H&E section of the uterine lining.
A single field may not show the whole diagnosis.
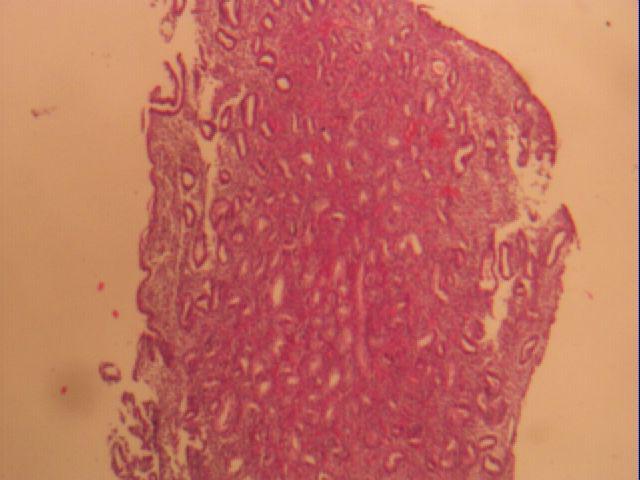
Impression: benign endometrial polyp.